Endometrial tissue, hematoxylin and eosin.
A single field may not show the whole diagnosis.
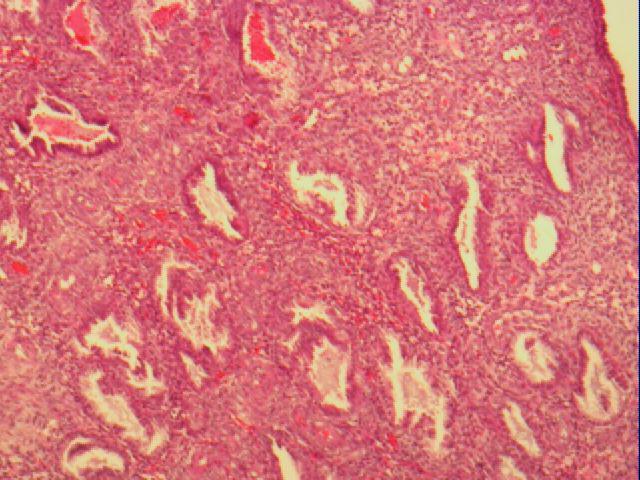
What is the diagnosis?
Normal endometrium, secretory (luteal) phase.